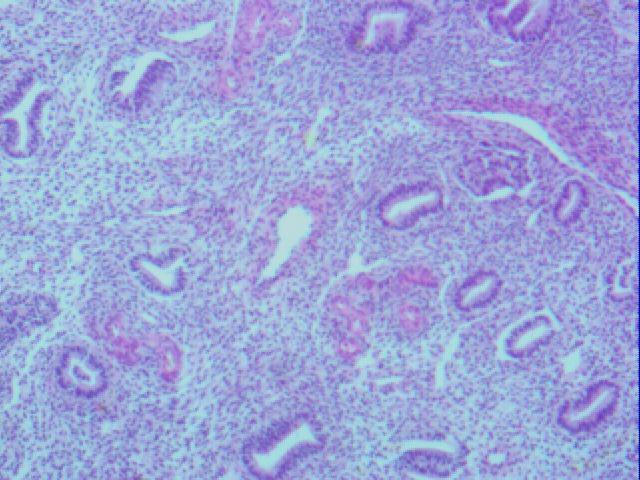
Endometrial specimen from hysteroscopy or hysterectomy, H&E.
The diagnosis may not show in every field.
Diagnosis: endometrial polyp.